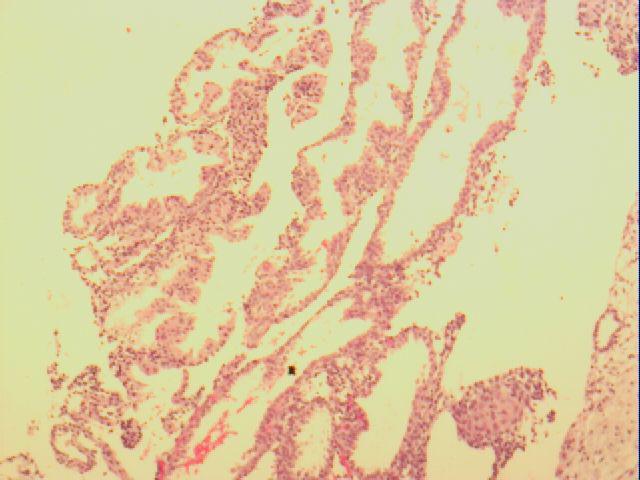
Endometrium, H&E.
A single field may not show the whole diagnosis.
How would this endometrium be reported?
Normal secretory endometrium.